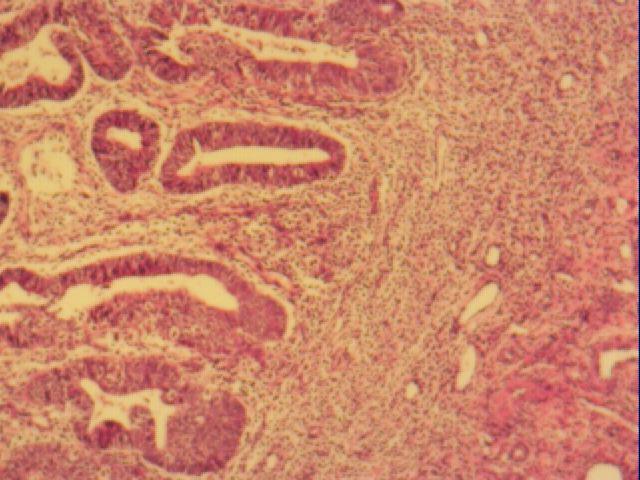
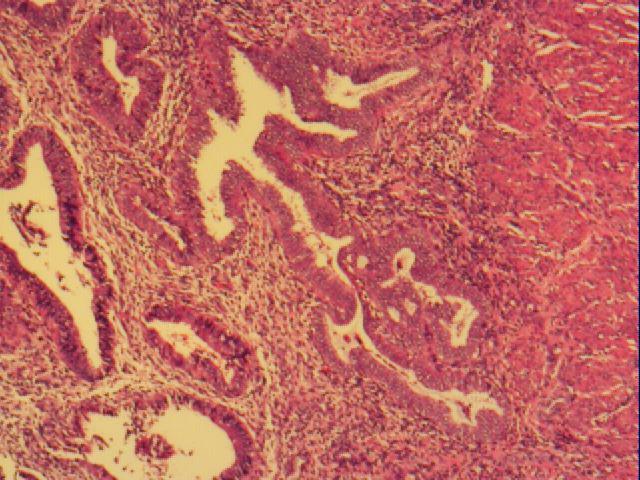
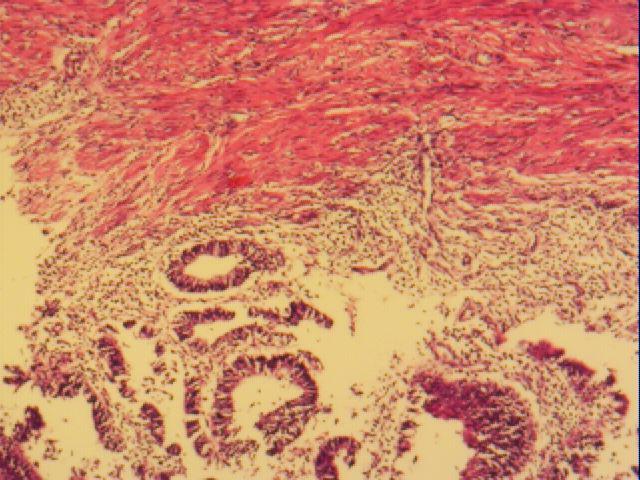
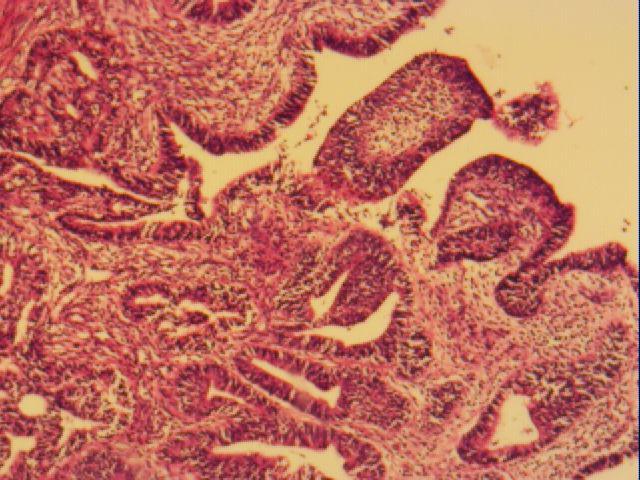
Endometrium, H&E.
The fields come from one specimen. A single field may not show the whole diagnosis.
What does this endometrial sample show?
Adenocarcinoma of the endometrium.